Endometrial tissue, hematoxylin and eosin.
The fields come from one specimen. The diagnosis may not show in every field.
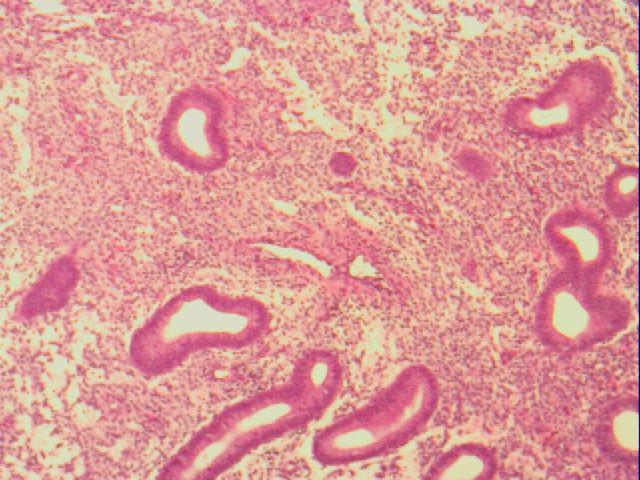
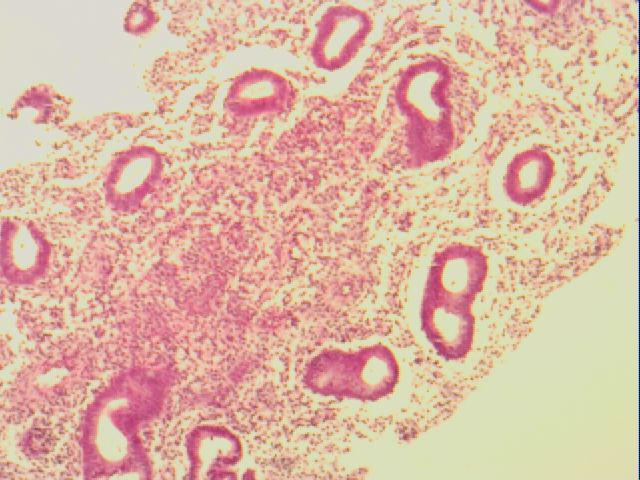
Appearances are of a benign endometrial polyp.